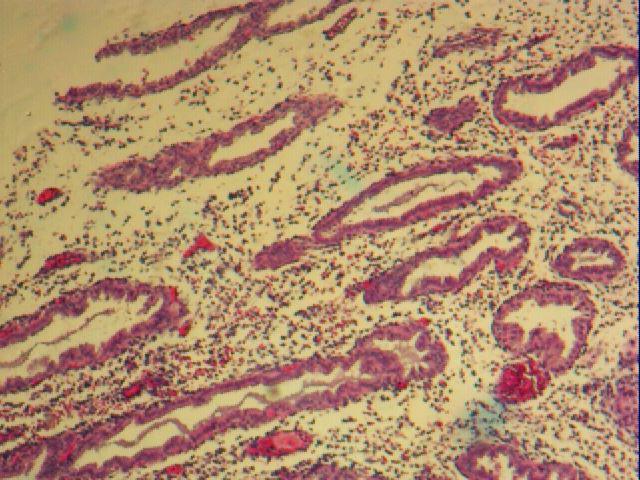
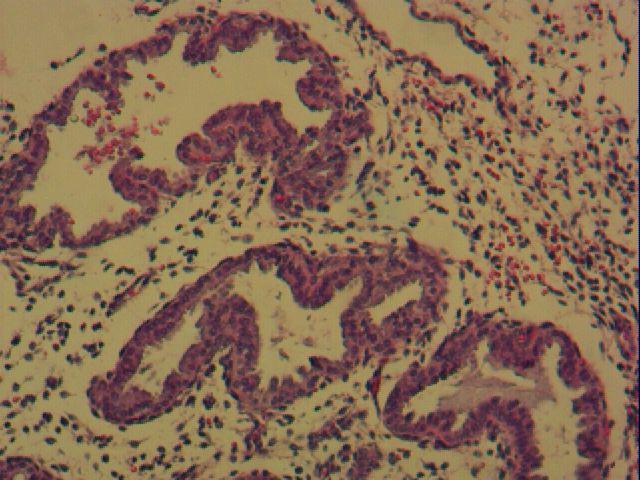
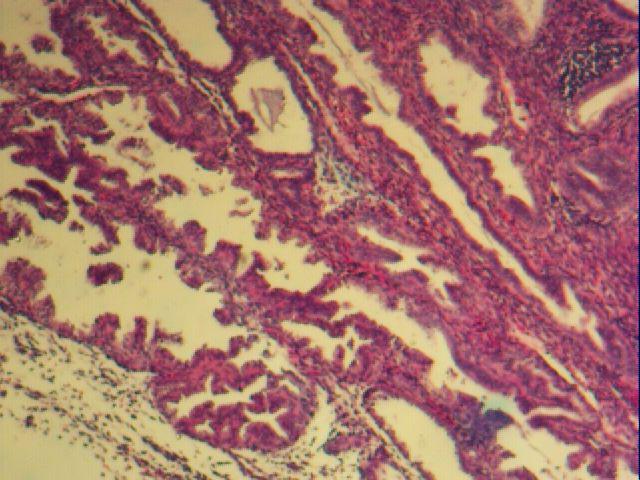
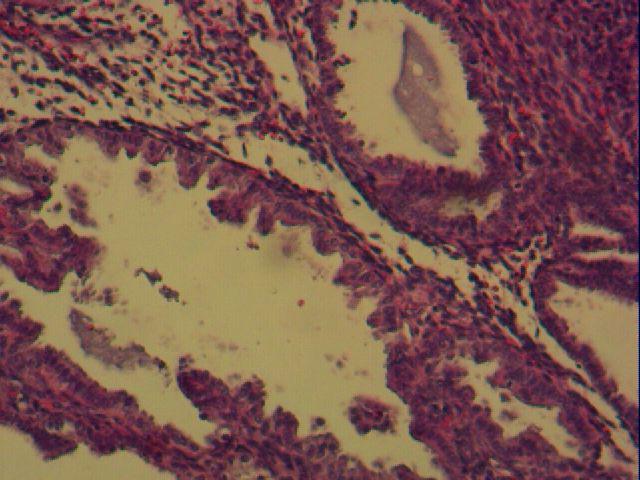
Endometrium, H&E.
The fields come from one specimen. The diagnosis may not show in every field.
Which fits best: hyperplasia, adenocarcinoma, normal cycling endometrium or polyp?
Normal cycling endometrium.
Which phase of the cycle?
Secretory.